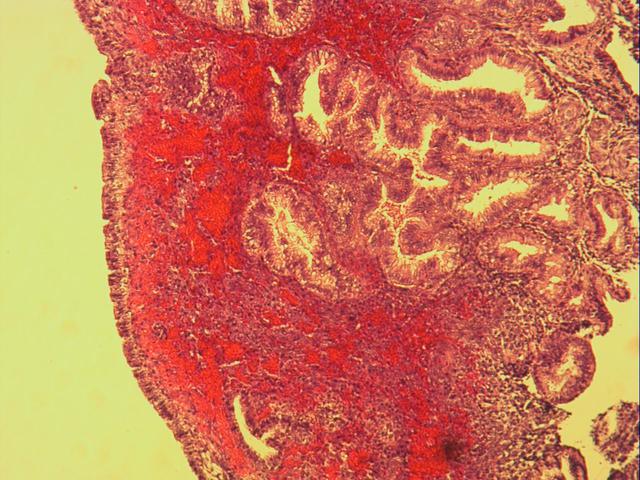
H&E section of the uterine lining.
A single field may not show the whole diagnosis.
Appearances are of normal secretory endometrium.